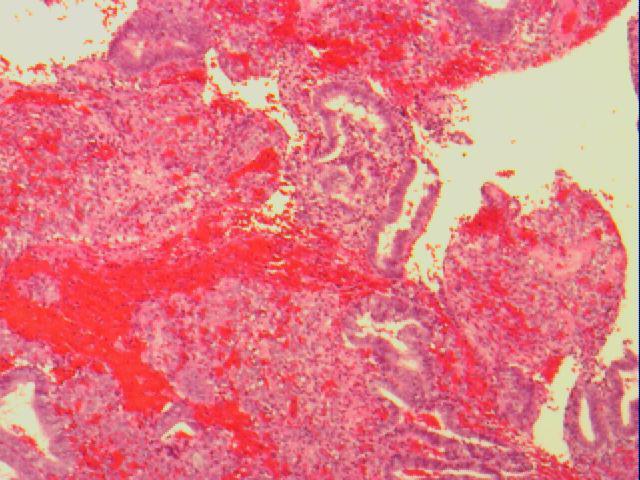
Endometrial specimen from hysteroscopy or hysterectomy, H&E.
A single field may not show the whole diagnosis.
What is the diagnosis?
Normal proliferative endometrium.